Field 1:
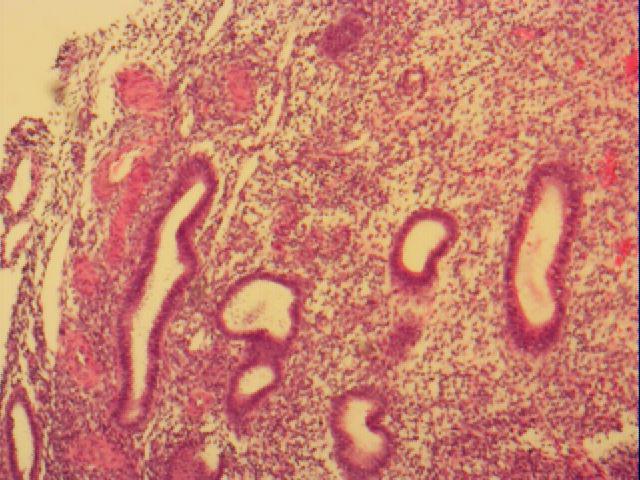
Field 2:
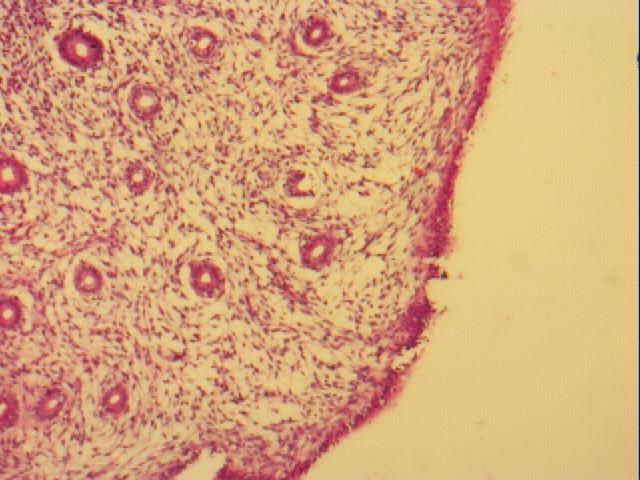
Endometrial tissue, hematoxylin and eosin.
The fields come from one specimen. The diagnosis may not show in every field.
Diagnosis: endometrial polyp.